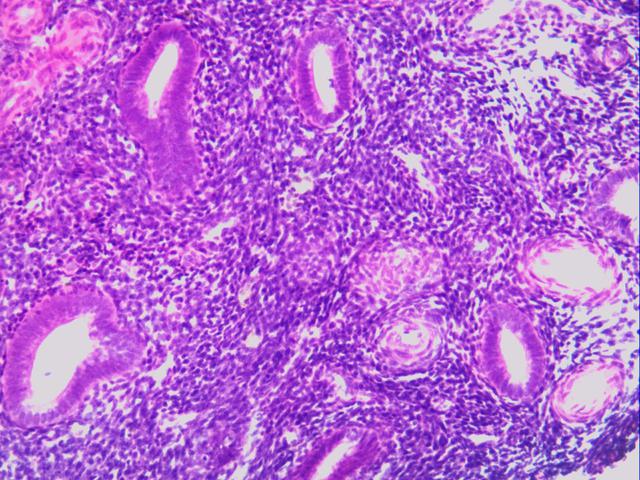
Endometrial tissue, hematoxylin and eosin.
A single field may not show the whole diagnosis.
Impression: benign endometrial polyp.